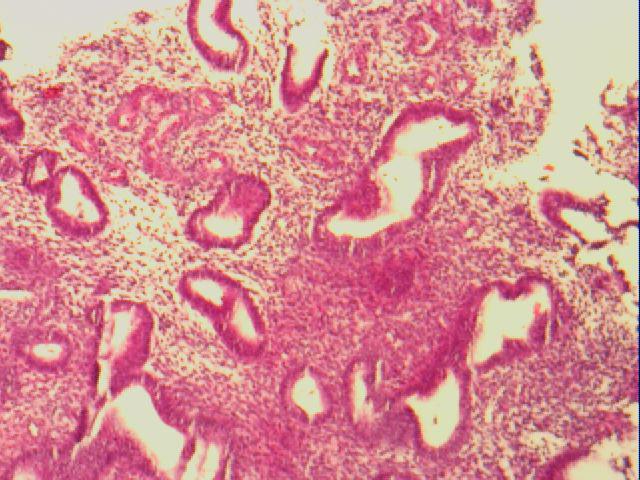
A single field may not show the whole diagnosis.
Endometrium, H&E.
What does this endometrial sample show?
Benign endometrial polyp.